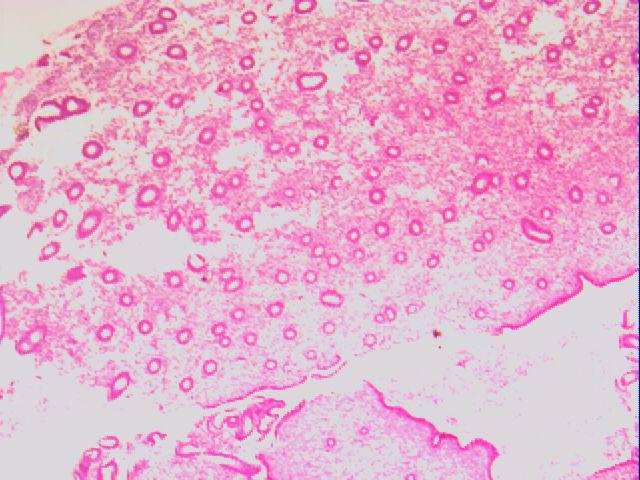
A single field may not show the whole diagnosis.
H&E section of the uterine lining.
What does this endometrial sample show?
Proliferative-phase endometrium.